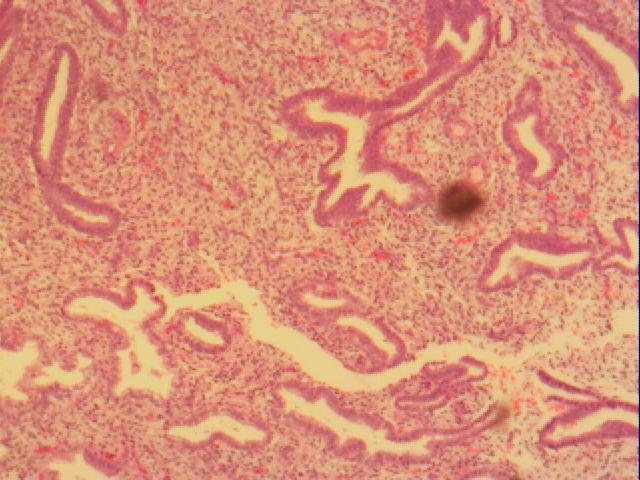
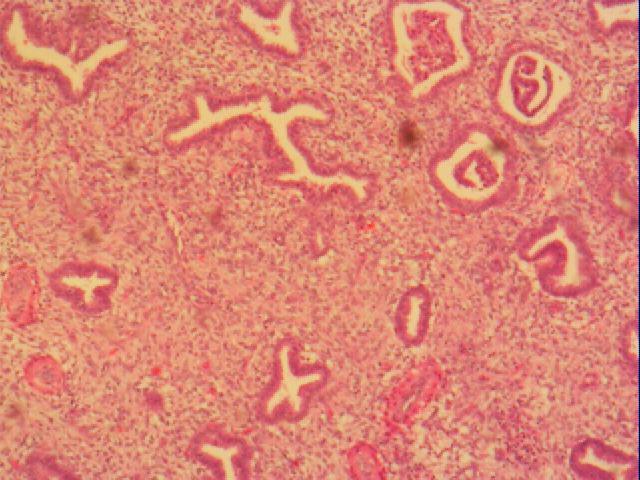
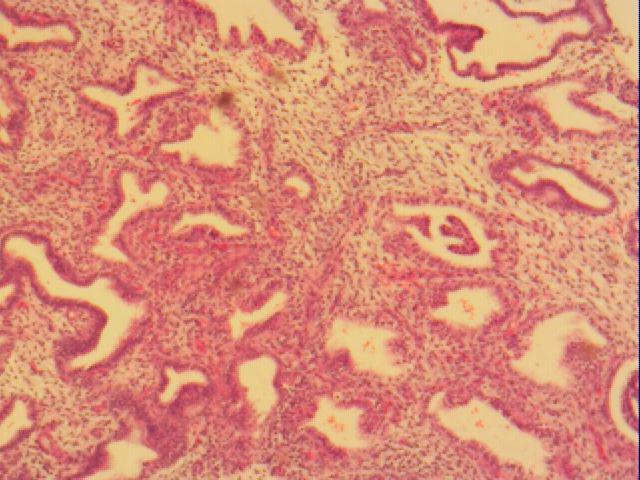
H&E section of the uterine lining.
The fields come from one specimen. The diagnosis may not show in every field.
Impression: secretory-phase endometrium.